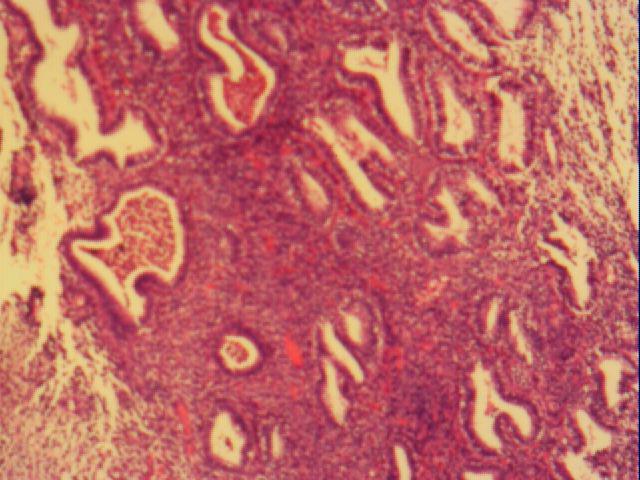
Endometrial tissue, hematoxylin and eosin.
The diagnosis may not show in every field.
Diagnosis: normal secretory endometrium.